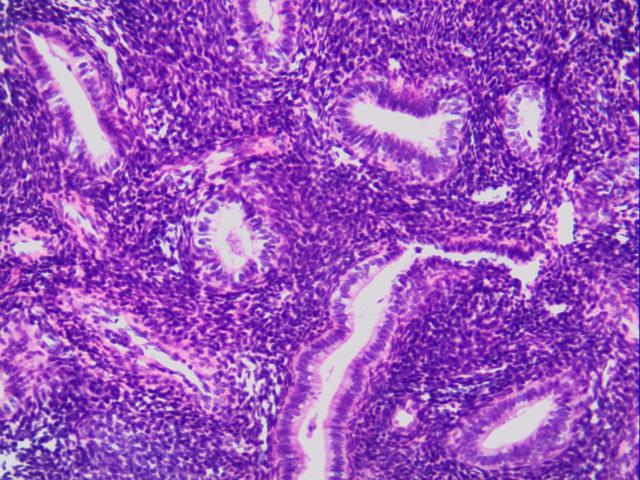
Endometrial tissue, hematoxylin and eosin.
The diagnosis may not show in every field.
The findings are those of a benign endometrial polyp.